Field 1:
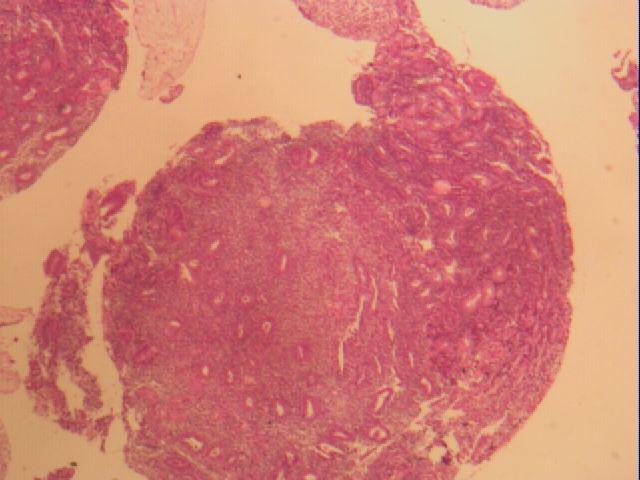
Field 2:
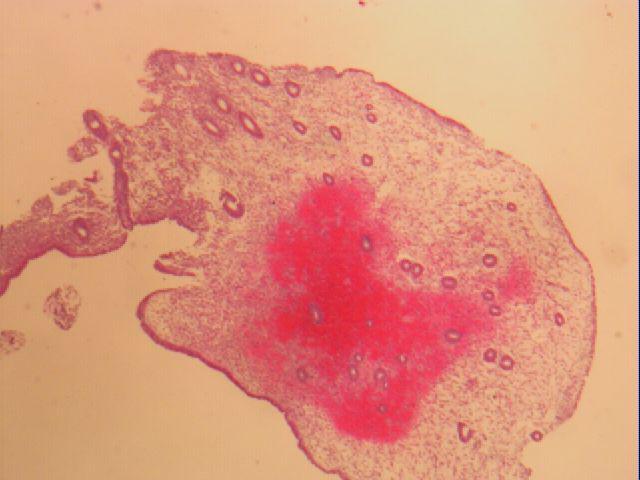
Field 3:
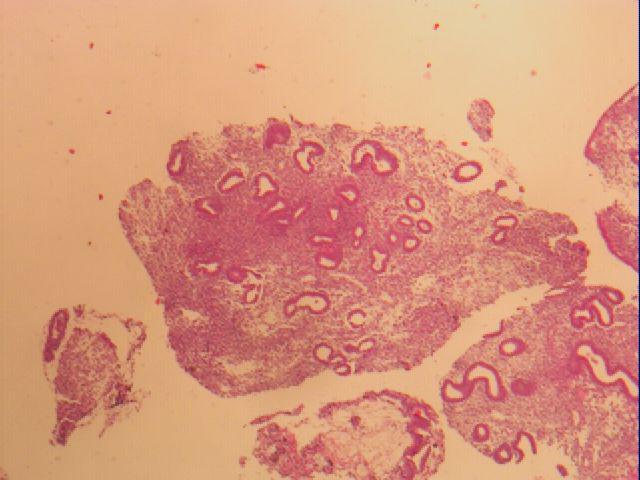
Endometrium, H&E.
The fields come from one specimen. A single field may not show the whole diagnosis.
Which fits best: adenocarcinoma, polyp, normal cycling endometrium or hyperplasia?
Polyp.